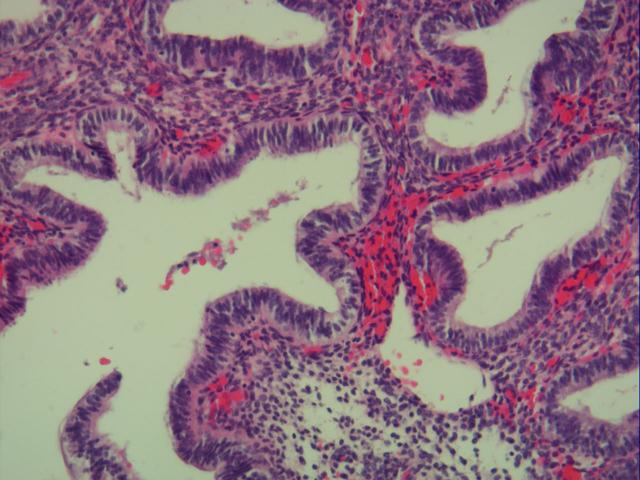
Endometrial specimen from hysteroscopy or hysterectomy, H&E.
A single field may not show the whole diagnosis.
The findings are those of normal endometrium, secretory (luteal) phase.